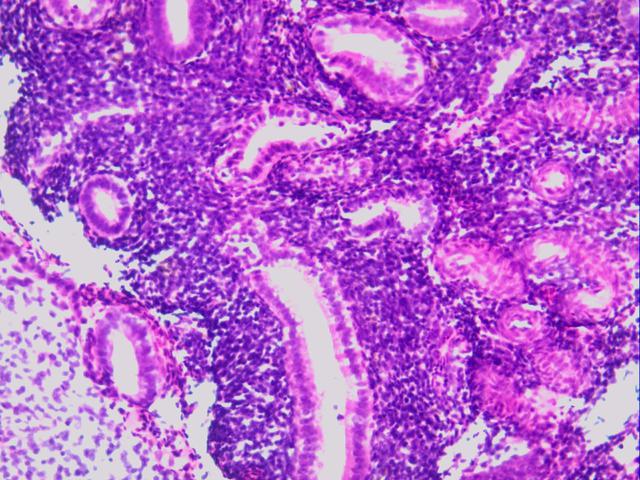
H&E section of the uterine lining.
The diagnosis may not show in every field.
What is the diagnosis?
Benign endometrial polyp.